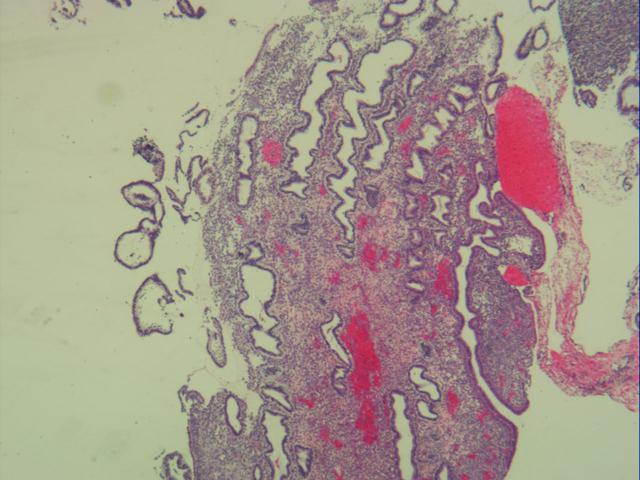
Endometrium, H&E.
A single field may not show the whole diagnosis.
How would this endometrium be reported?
Normal endometrium, secretory (luteal) phase.